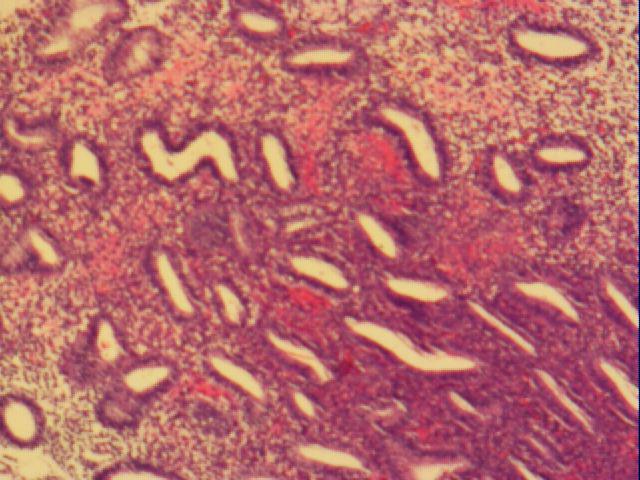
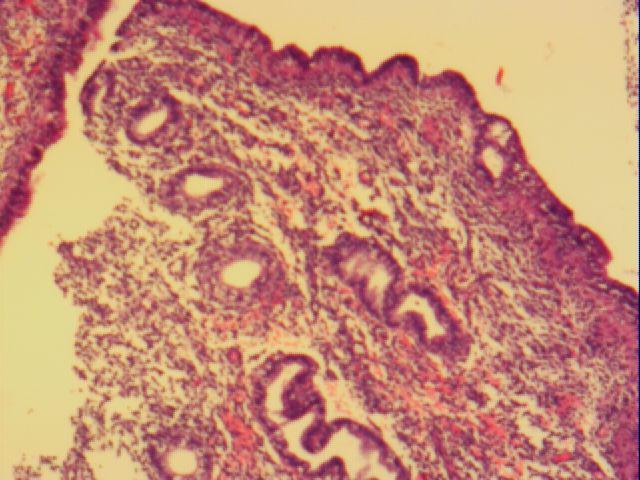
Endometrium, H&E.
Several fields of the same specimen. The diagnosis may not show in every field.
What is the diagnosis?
Endometrial polyp.